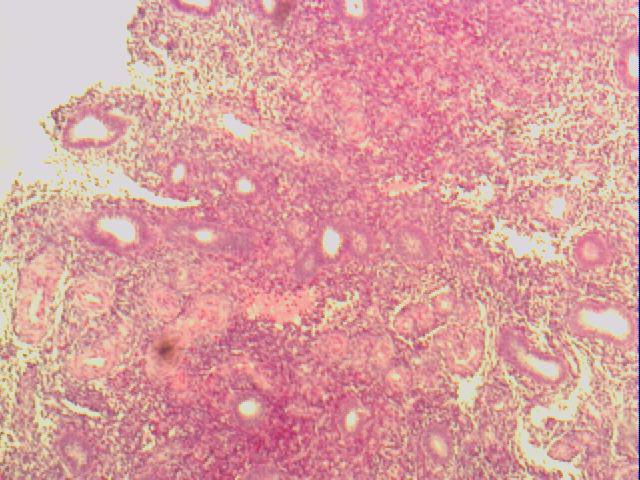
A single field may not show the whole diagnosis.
Endometrial specimen from hysteroscopy or hysterectomy, H&E.
Impression: normal endometrium, proliferative (follicular) phase.